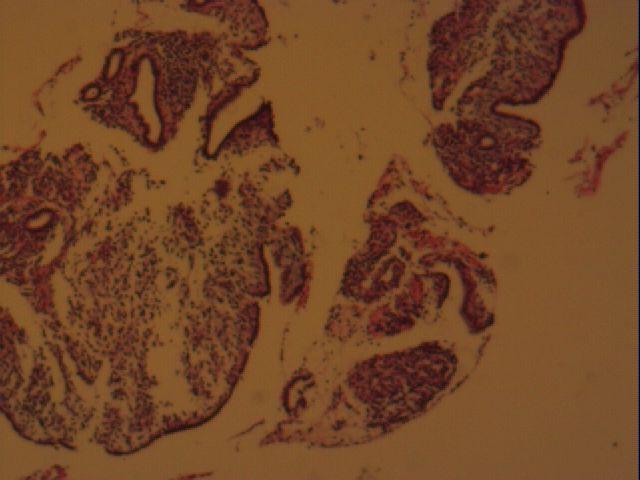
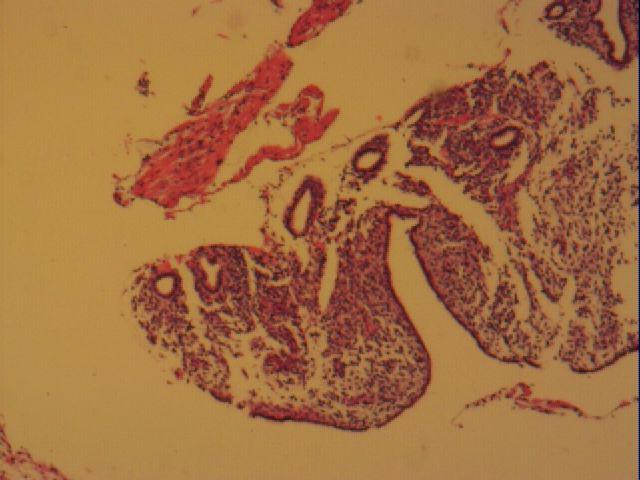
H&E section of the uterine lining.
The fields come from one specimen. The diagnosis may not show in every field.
Impression: normal endometrium, proliferative (follicular) phase.